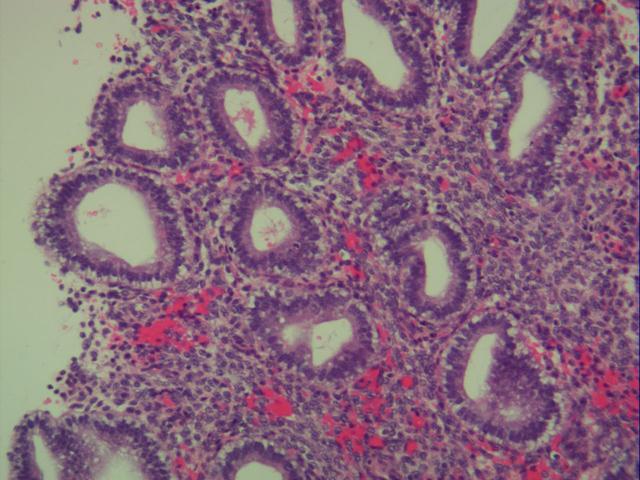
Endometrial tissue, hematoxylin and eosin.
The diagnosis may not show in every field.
Impression: normal endometrium, secretory (luteal) phase.